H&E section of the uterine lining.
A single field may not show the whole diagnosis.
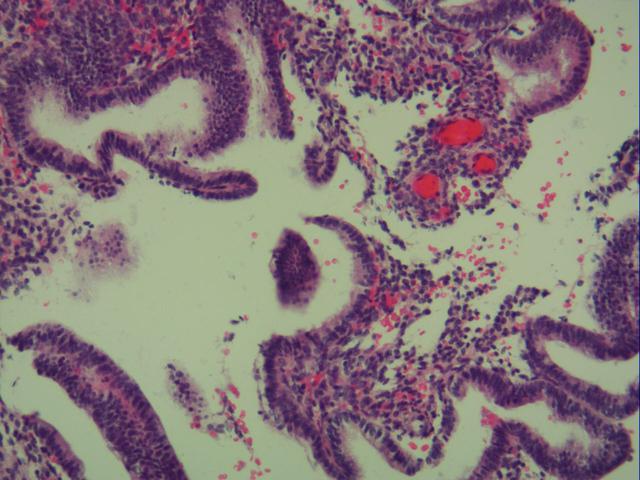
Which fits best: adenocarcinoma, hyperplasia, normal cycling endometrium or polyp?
Normal cycling endometrium.
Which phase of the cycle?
Secretory.